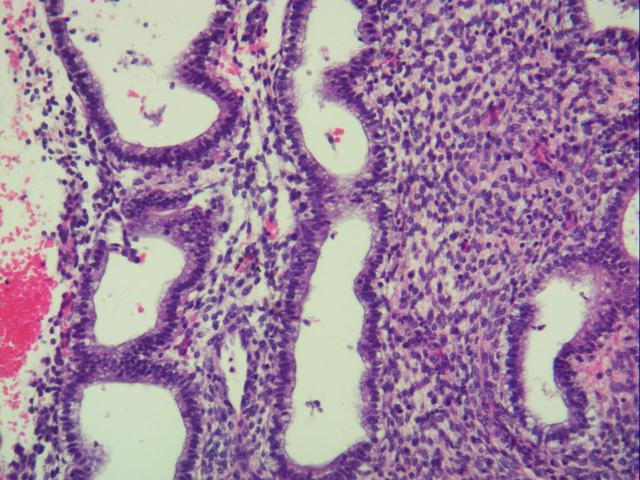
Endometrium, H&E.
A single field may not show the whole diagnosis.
The findings are those of normal secretory endometrium.